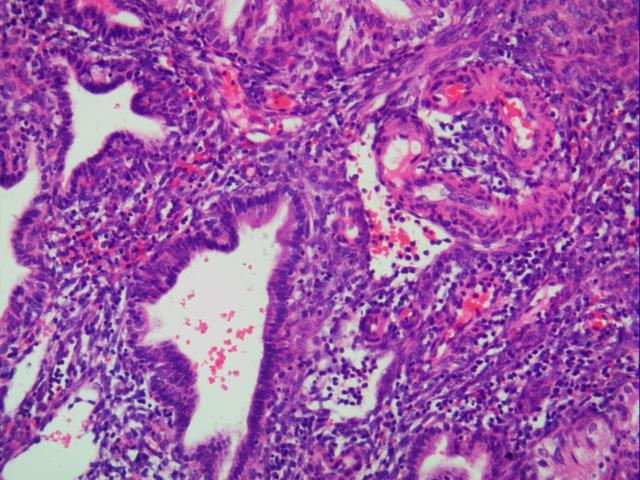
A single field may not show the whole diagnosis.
H&E section of the uterine lining.
Diagnosis: endometrial polyp.